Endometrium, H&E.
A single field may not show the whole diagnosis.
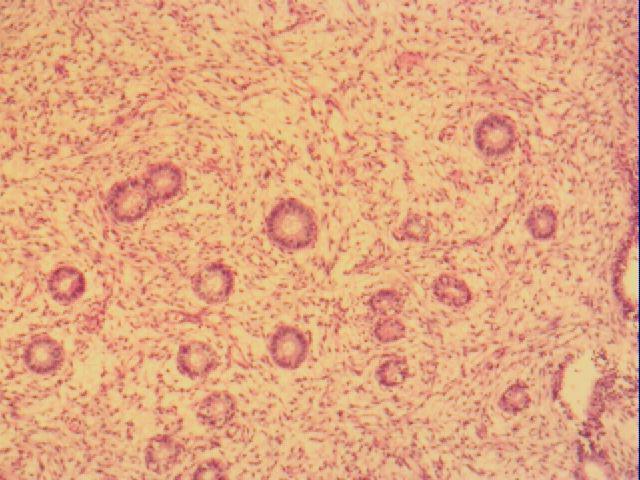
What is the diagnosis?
Normal proliferative endometrium.